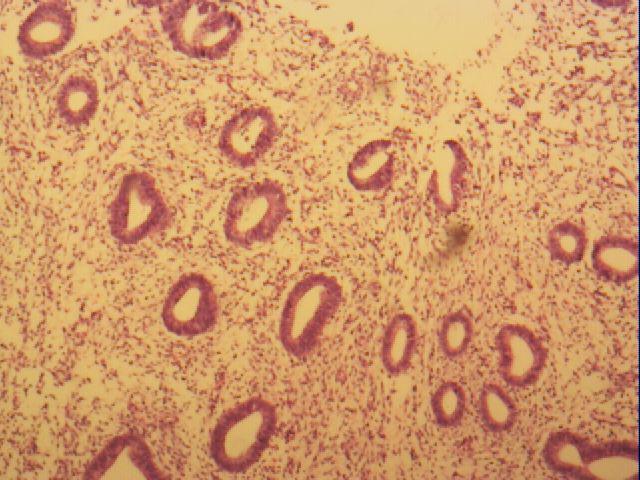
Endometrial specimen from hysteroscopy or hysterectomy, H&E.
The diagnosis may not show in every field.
Diagnosis: normal endometrium, proliferative (follicular) phase.